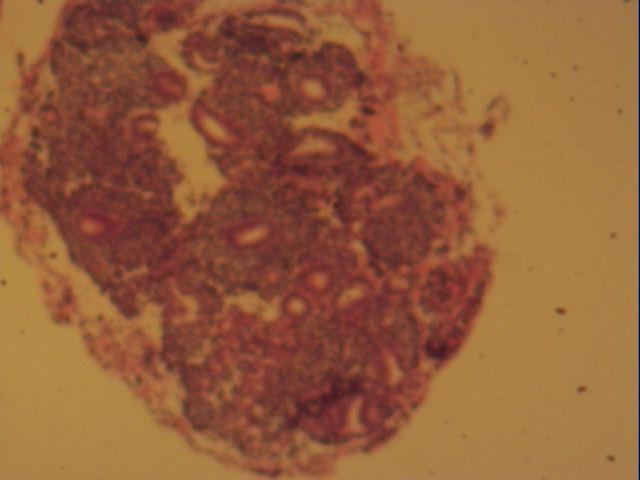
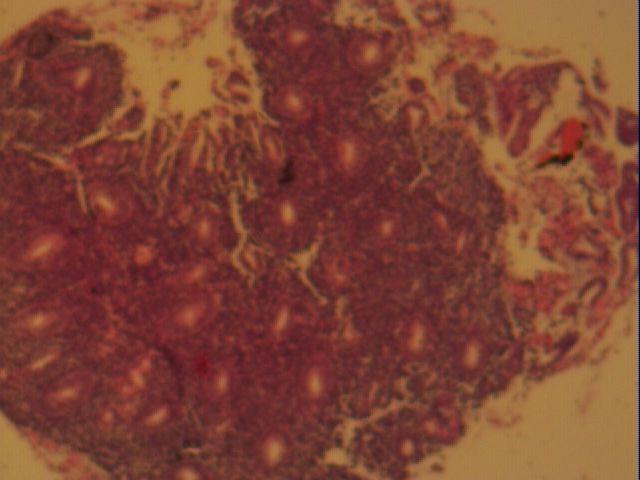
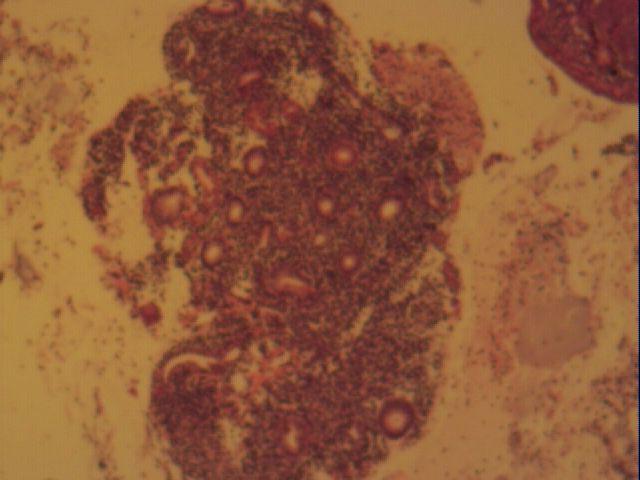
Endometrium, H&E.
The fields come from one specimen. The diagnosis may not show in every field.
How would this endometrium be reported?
Normal endometrium, proliferative (follicular) phase.